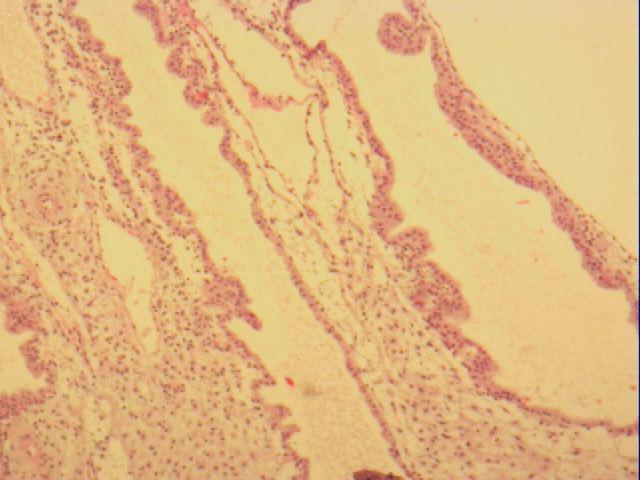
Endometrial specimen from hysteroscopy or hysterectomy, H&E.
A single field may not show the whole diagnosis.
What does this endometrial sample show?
Secretory-phase endometrium.